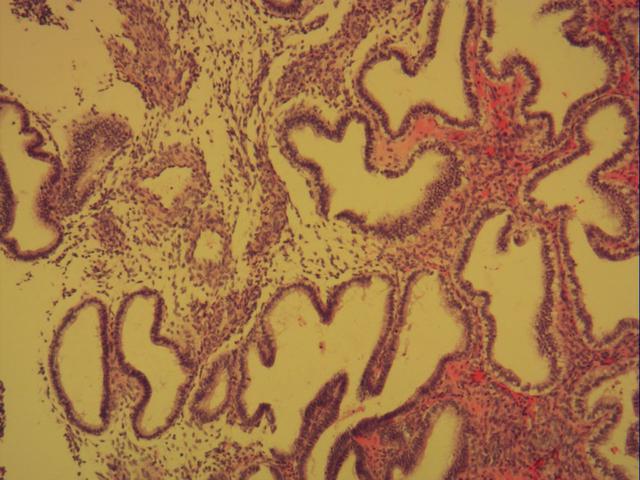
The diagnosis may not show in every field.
Endometrium, H&E.
Appearances are of secretory-phase endometrium.